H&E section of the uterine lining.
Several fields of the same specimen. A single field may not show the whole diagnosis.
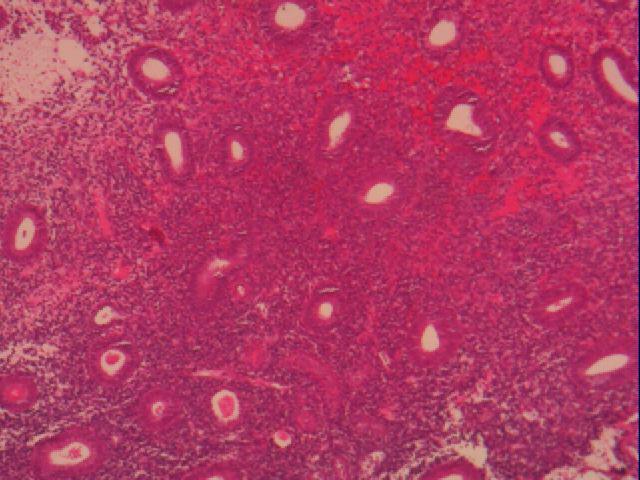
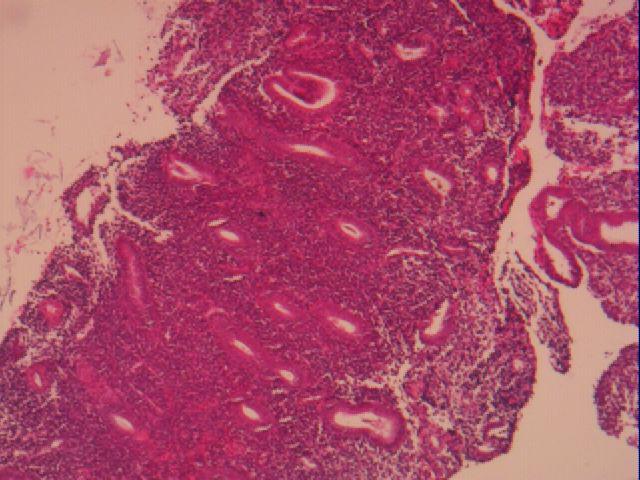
The findings are those of an endometrial polyp.